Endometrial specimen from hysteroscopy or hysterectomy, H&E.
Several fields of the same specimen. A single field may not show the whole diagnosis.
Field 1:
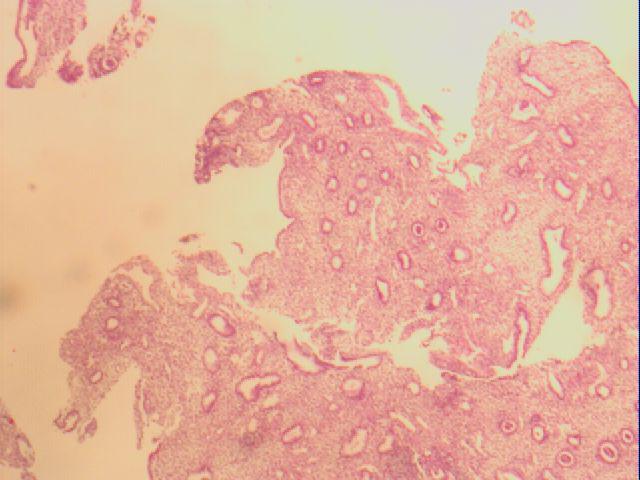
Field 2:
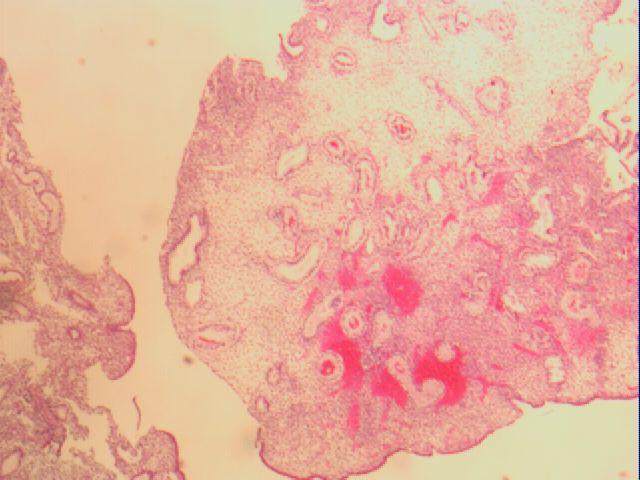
Diagnosis: normal secretory endometrium.